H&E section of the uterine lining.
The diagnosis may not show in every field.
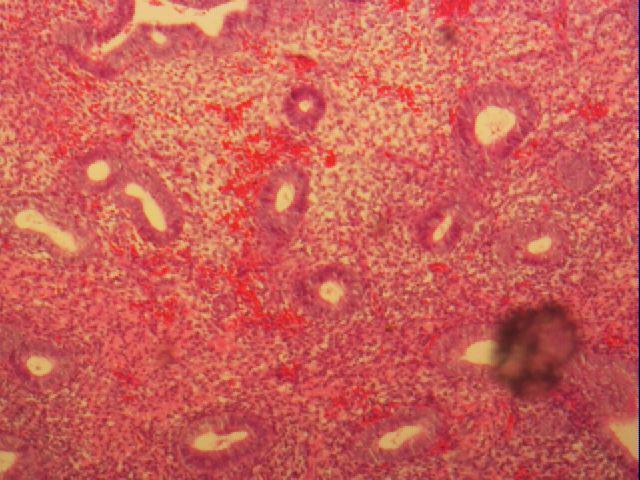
Diagnosis: normal proliferative endometrium.